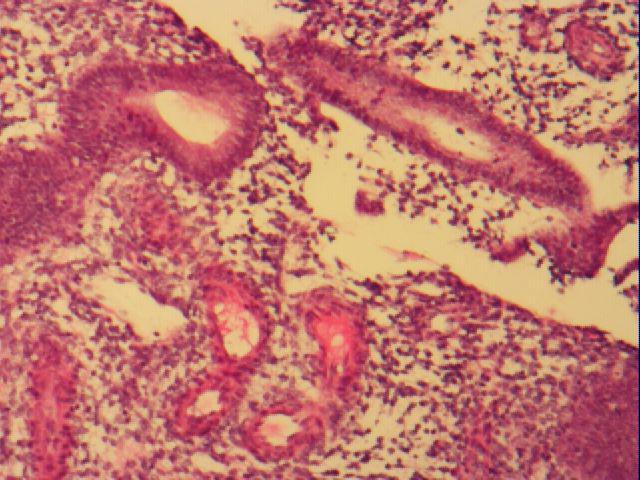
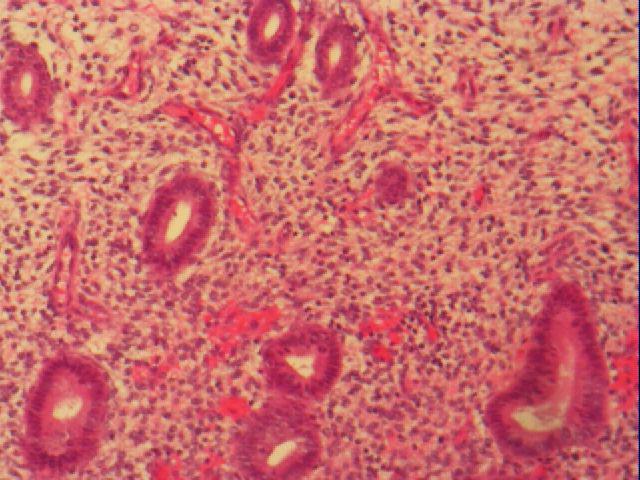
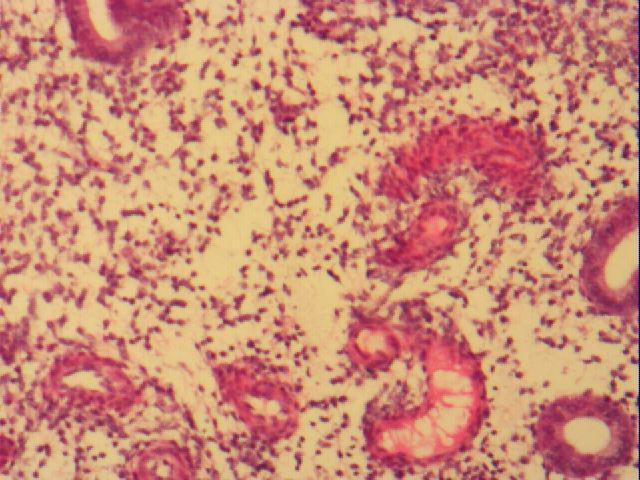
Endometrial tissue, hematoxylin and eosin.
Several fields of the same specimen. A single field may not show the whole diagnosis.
Diagnosis: benign endometrial polyp.